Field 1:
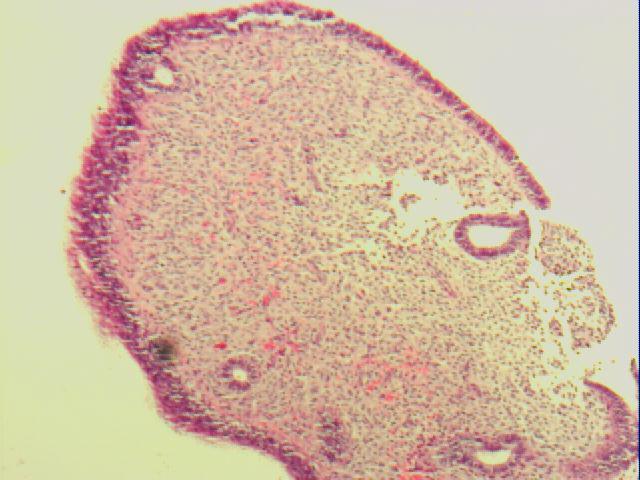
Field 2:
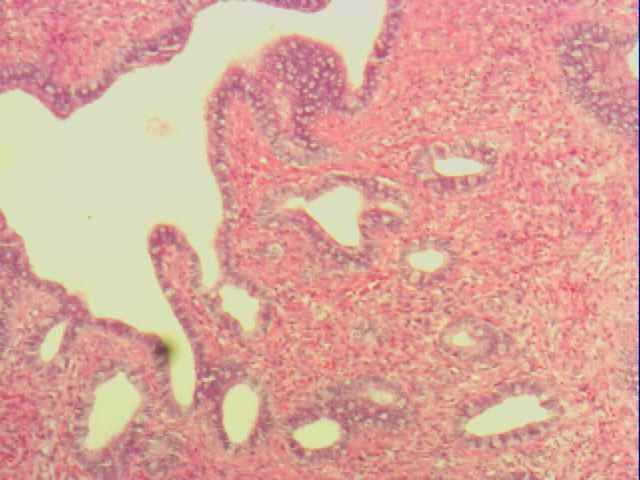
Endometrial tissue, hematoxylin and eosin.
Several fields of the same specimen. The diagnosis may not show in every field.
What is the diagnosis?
Endometrial polyp.